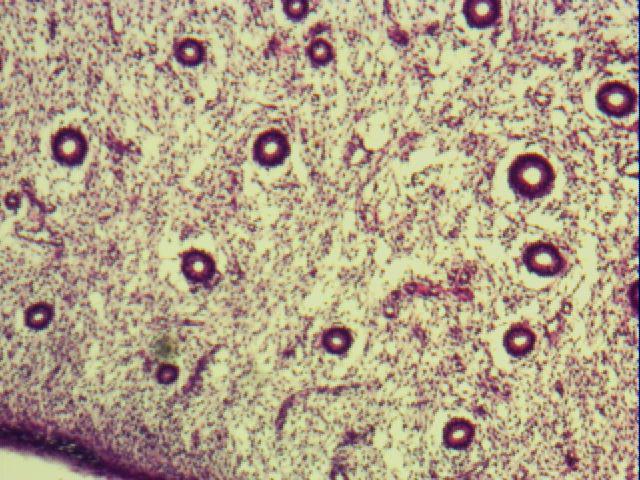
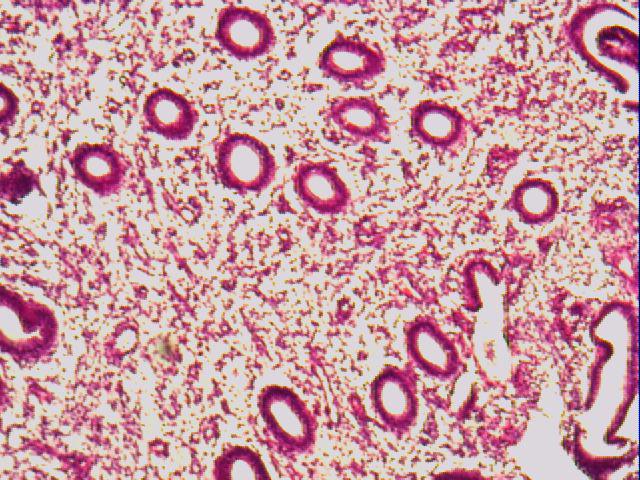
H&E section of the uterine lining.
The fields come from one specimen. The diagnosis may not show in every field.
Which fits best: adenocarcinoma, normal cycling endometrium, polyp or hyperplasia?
Normal cycling endometrium.
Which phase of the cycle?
Proliferative.